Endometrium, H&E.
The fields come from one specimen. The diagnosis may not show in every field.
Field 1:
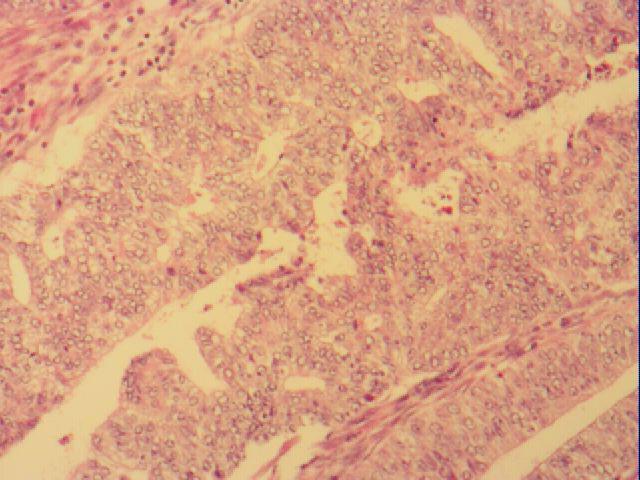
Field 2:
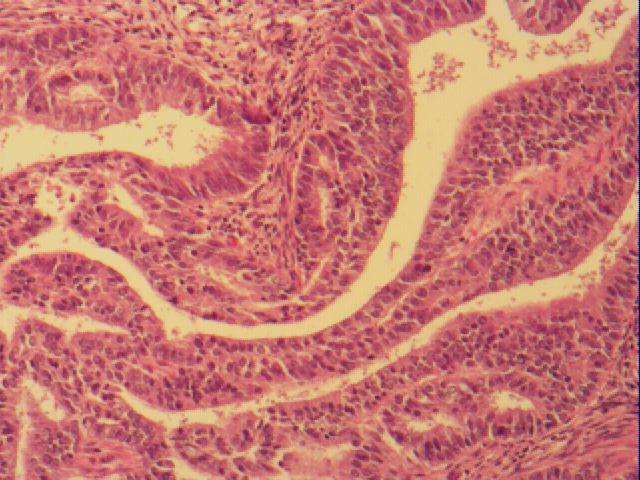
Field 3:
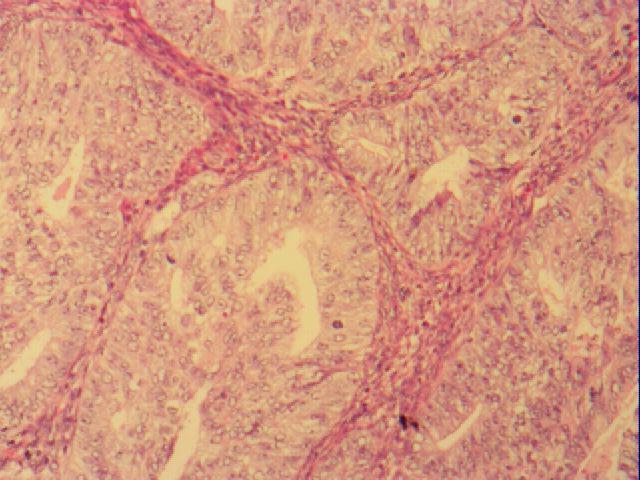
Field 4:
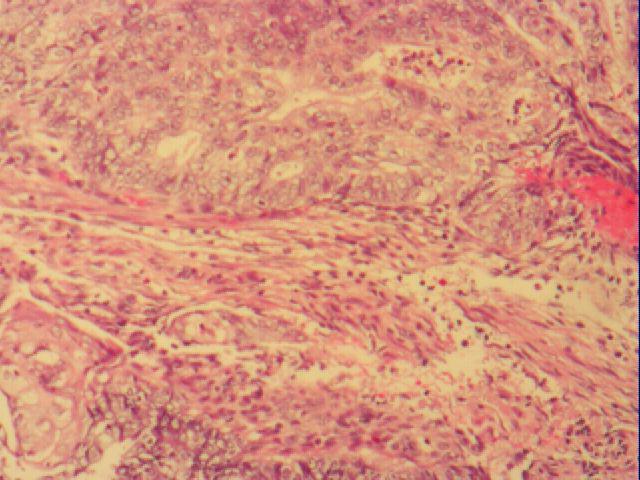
Diagnosis: endometrial adenocarcinoma.